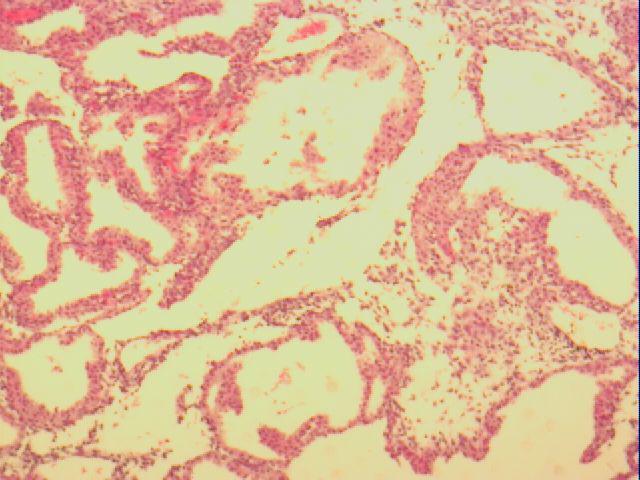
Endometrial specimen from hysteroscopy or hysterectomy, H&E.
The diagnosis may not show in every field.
The findings are those of secretory-phase endometrium.